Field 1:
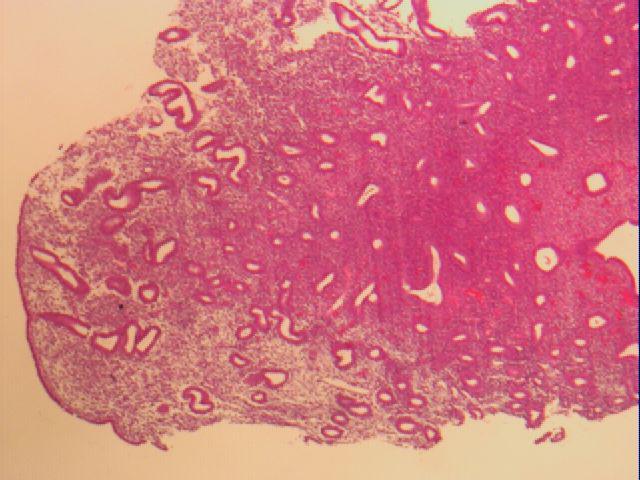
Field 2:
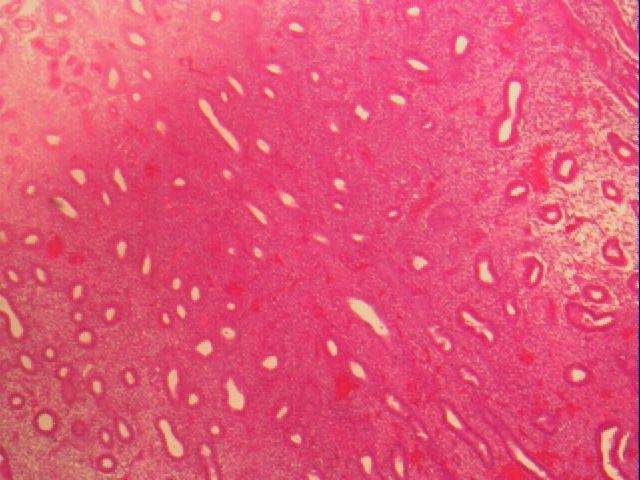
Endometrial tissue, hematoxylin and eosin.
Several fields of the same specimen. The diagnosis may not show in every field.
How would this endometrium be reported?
Benign endometrial polyp.